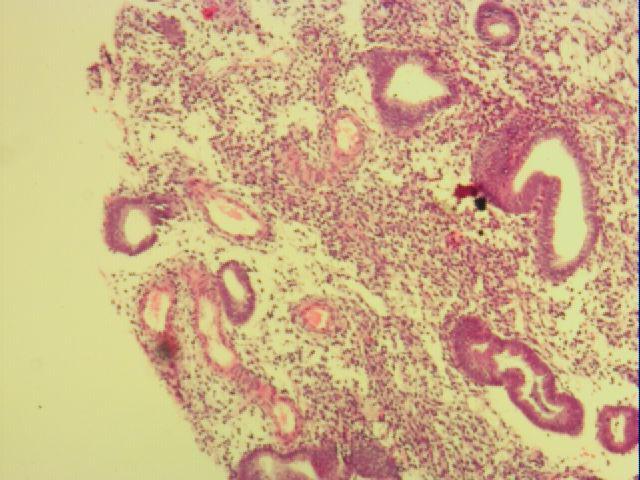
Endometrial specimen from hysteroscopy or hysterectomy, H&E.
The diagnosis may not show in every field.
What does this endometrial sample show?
Normal endometrium, proliferative (follicular) phase.